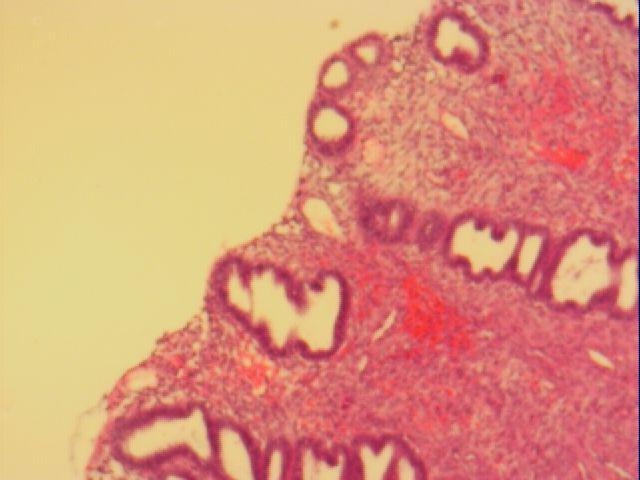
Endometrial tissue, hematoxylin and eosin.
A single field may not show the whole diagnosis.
The findings are those of normal secretory endometrium.